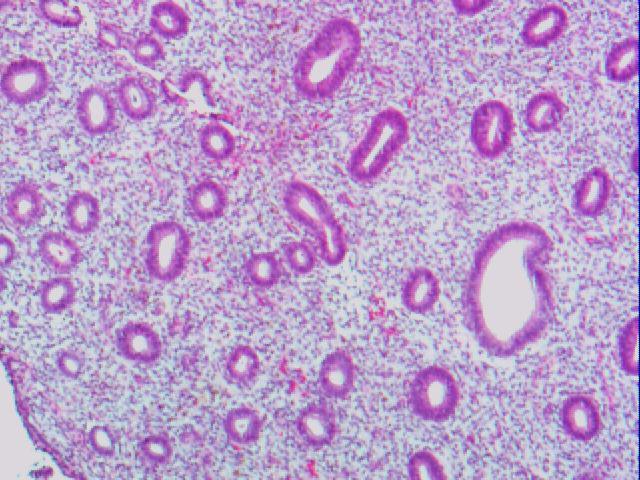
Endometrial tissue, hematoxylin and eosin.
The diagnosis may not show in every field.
The tissue shows a benign endometrial polyp.